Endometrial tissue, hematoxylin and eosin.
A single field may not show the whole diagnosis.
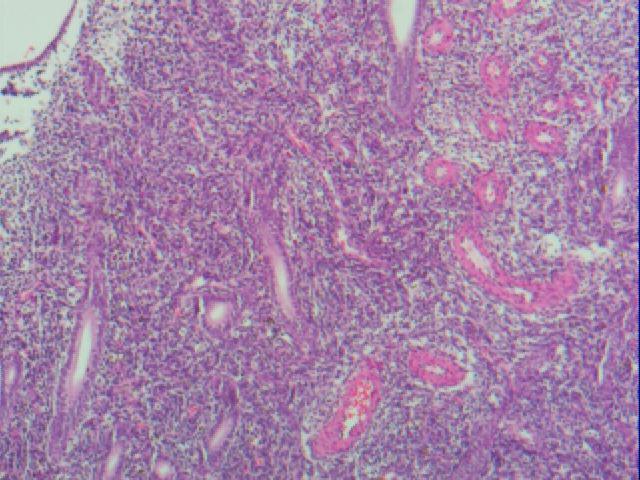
The findings are those of a benign endometrial polyp.